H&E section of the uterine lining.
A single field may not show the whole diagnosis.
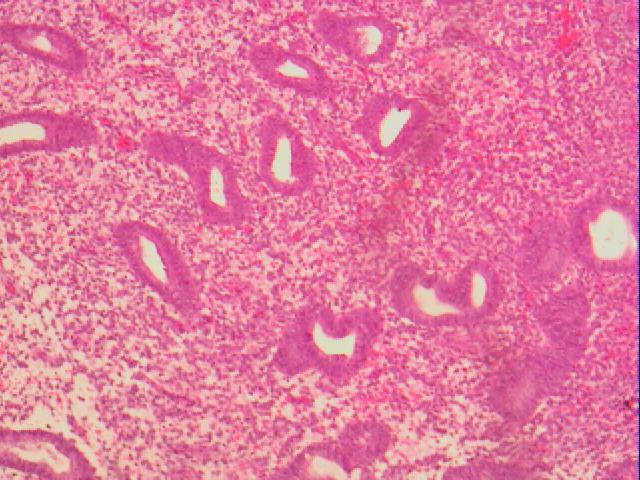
The findings are those of normal endometrium, proliferative (follicular) phase.